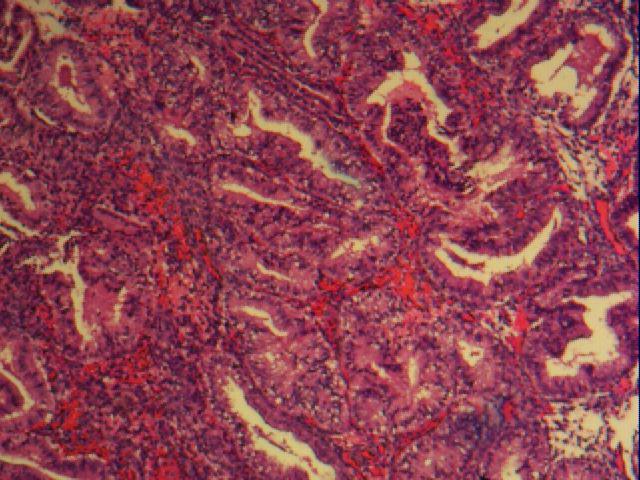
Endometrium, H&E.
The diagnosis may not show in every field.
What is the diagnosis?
Normal secretory endometrium.